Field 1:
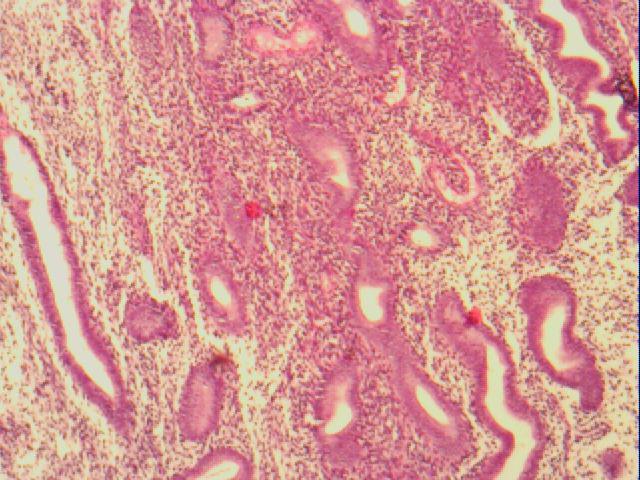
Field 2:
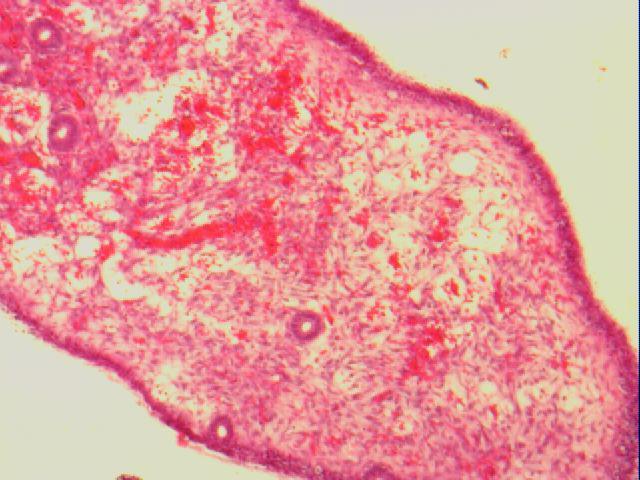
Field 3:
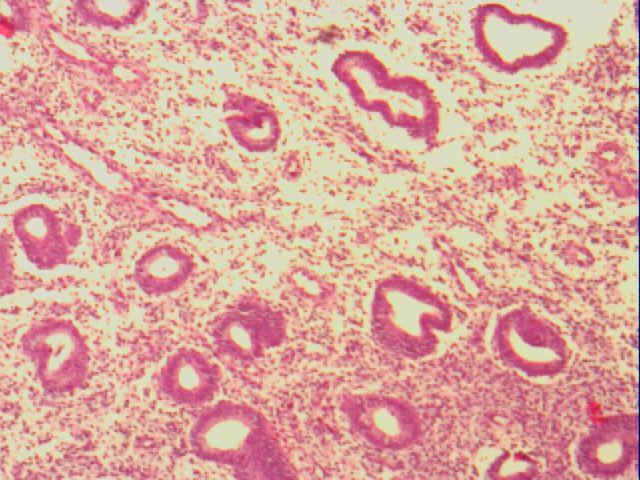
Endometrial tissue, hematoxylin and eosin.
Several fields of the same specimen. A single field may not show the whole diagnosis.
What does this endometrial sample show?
Endometrial polyp.